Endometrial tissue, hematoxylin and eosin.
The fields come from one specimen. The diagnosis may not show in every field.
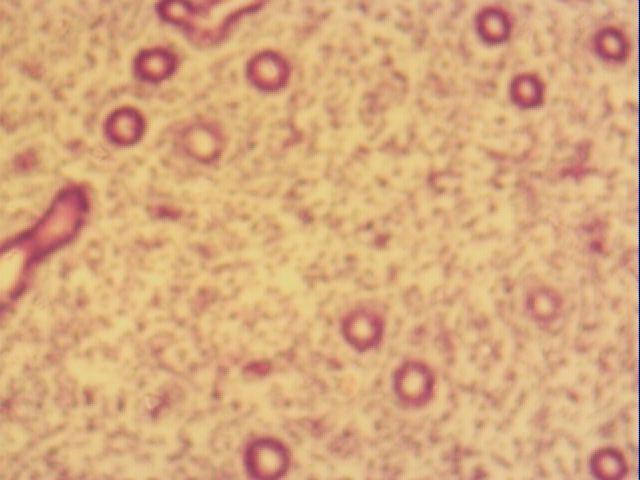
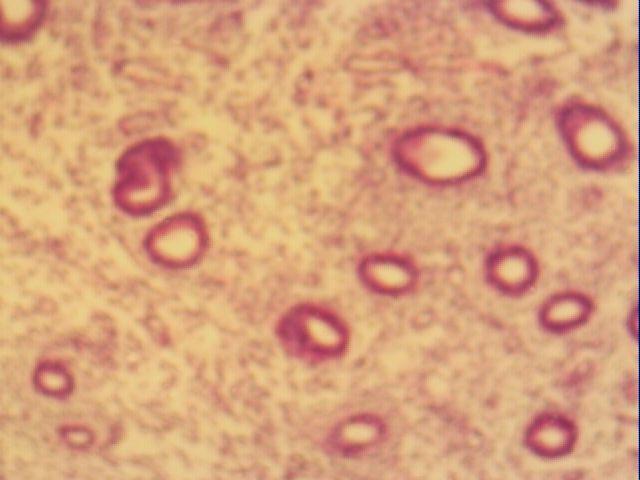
Impression: proliferative-phase endometrium.